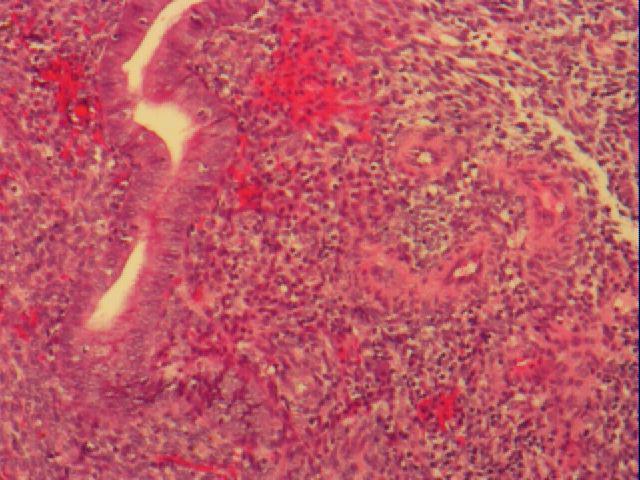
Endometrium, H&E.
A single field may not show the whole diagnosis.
The findings are those of an endometrial polyp.